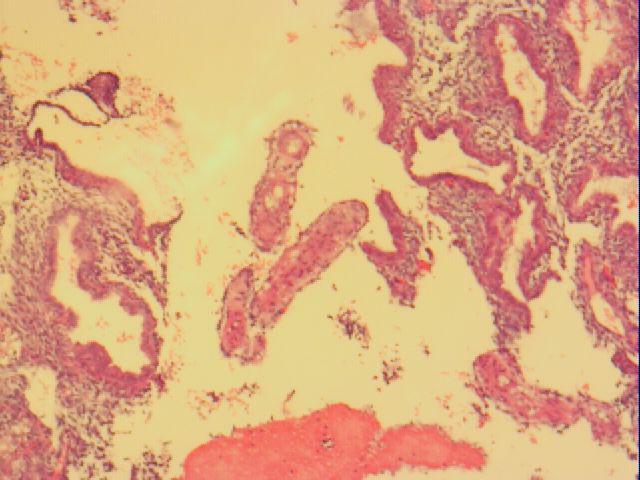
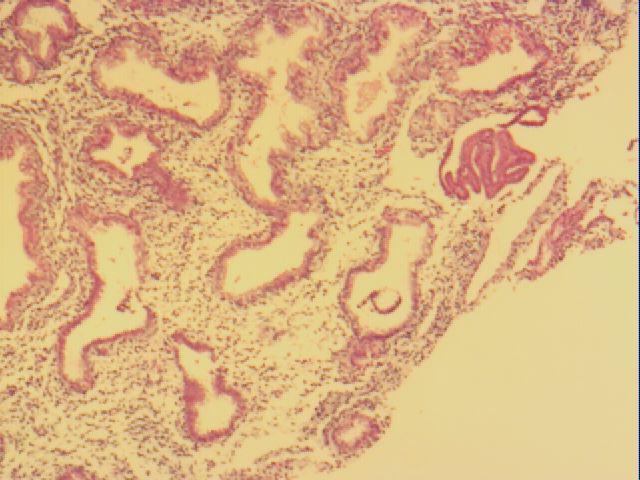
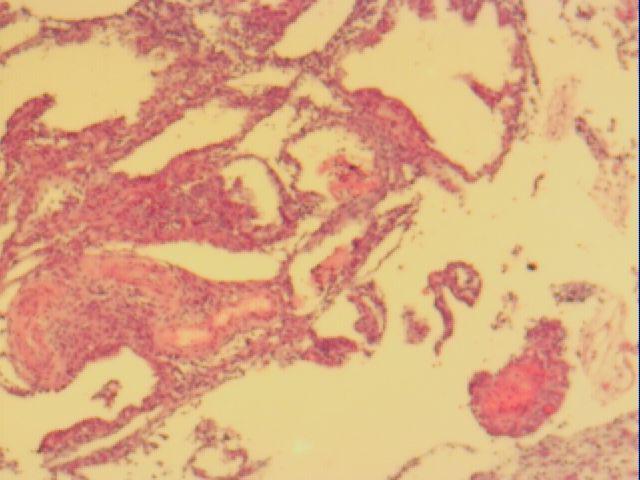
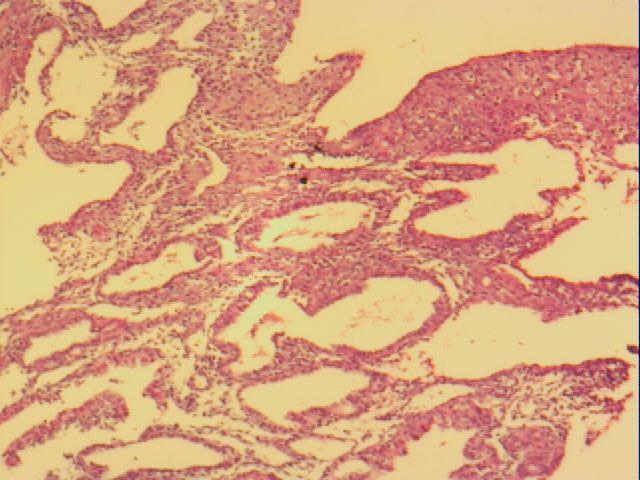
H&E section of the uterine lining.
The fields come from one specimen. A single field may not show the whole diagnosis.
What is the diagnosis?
Secretory-phase endometrium.